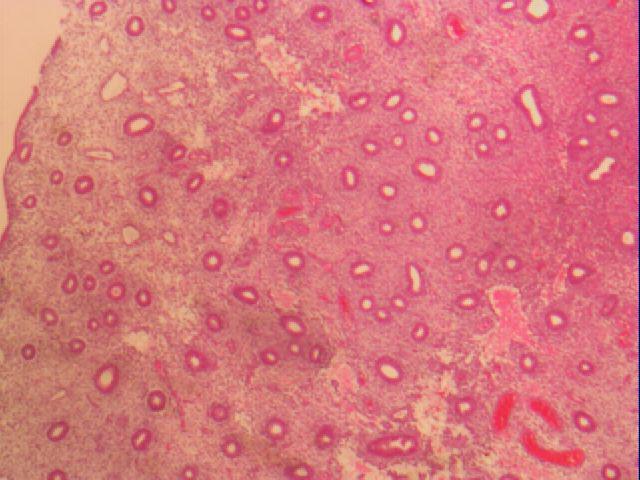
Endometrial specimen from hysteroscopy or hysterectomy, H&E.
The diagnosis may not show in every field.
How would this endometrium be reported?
Benign endometrial polyp.